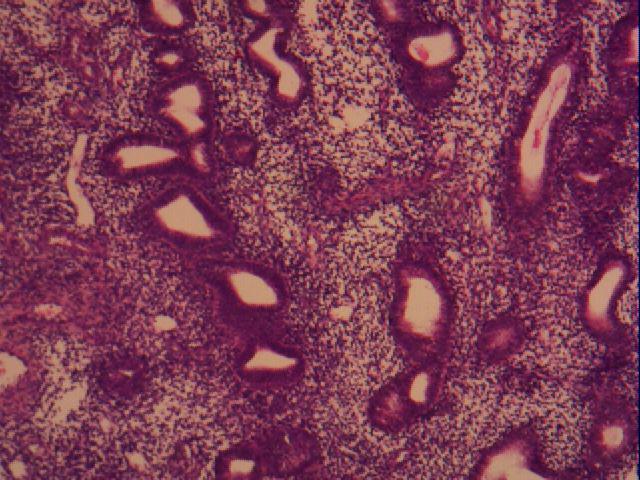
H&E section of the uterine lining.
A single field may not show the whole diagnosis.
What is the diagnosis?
Proliferative-phase endometrium.